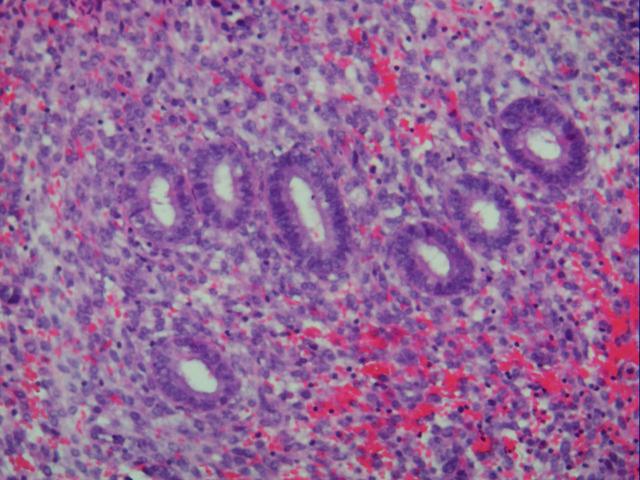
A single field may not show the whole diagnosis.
Endometrial tissue, hematoxylin and eosin.
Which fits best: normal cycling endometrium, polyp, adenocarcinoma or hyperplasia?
Normal cycling endometrium.
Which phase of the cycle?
Proliferative.